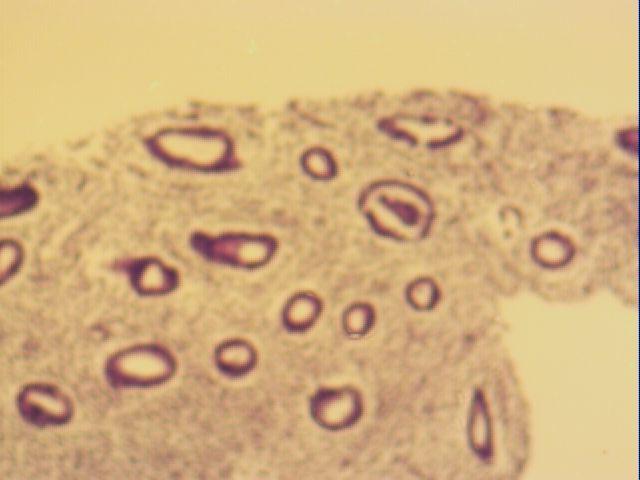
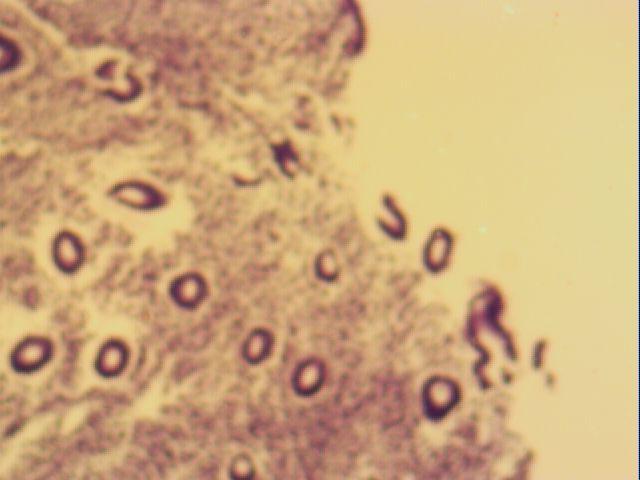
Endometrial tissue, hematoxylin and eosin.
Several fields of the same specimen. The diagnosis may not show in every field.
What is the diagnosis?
Normal endometrium, proliferative (follicular) phase.